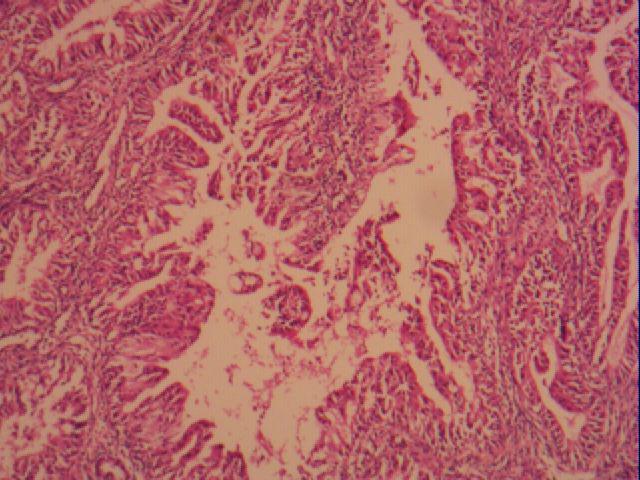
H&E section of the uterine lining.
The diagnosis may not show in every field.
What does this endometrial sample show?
Adenocarcinoma of the endometrium.